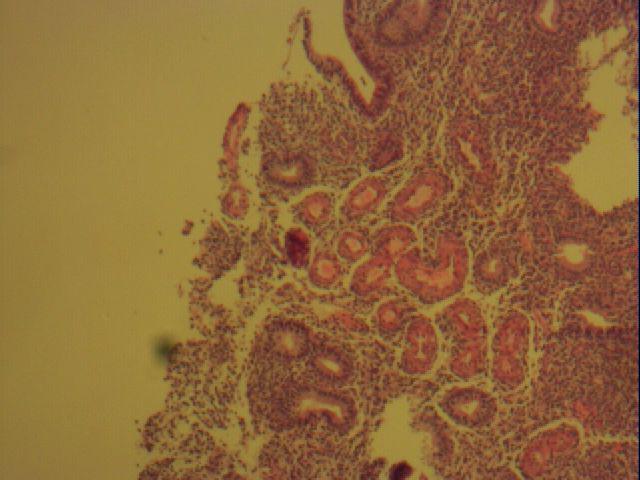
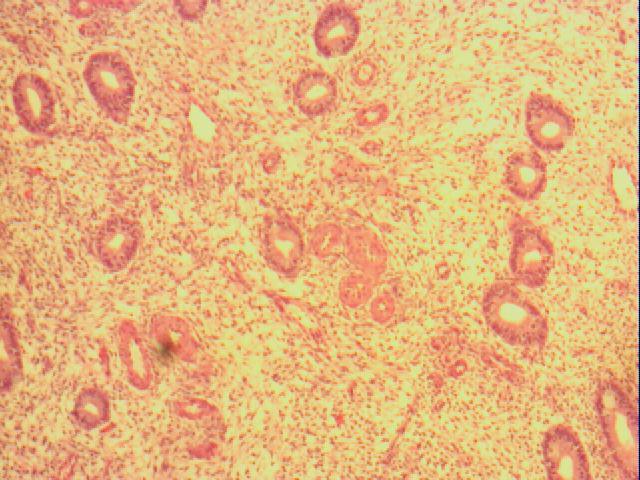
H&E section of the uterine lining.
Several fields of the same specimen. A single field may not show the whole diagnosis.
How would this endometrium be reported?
Benign endometrial polyp.